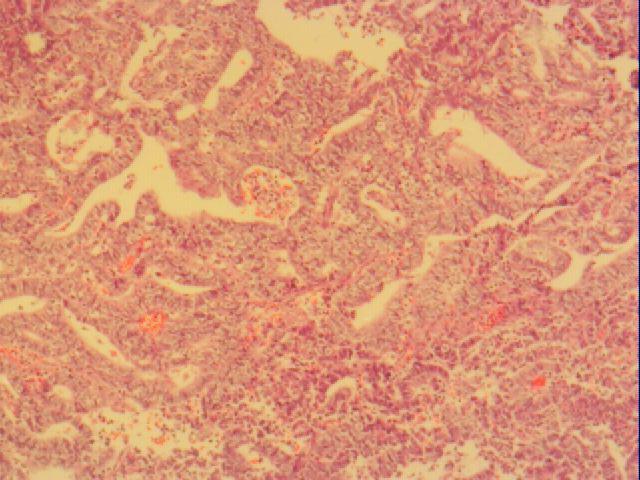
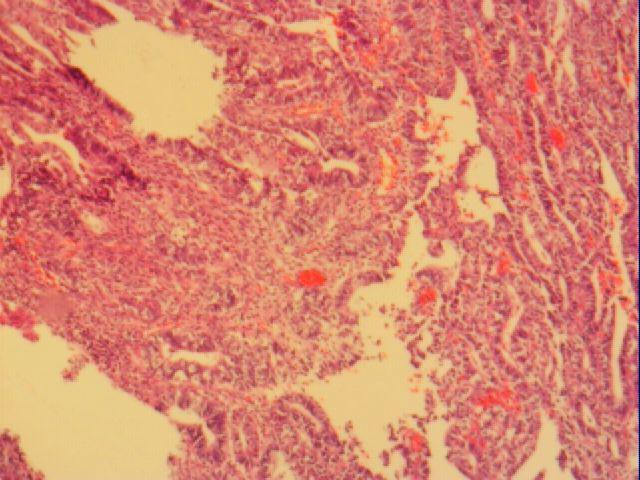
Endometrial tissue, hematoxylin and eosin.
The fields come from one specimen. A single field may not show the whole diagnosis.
Impression: adenocarcinoma of the endometrium.